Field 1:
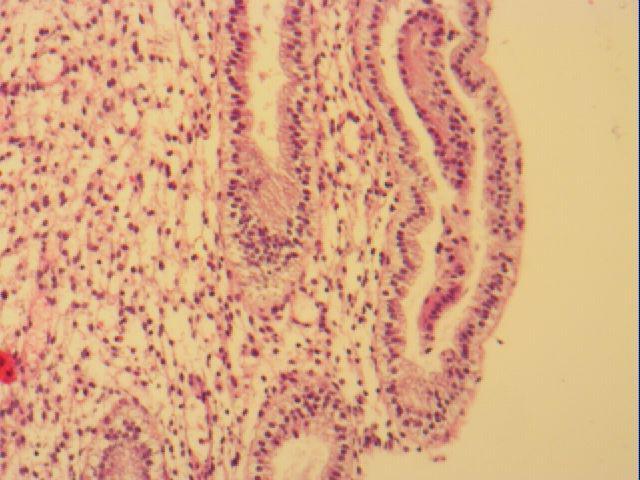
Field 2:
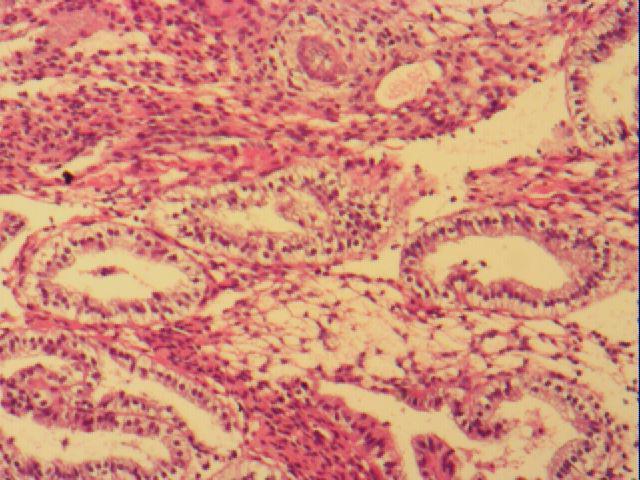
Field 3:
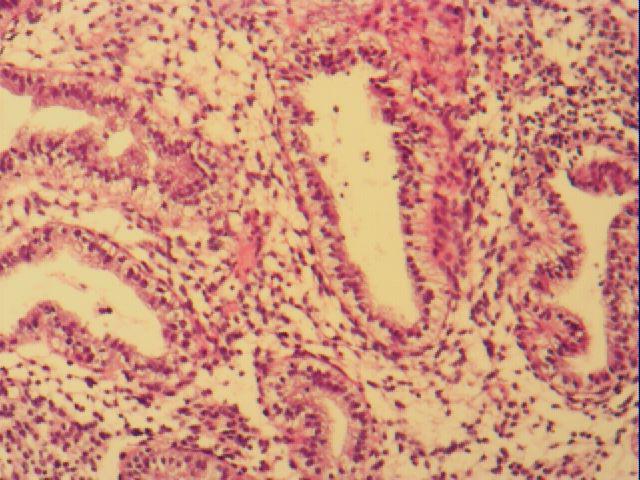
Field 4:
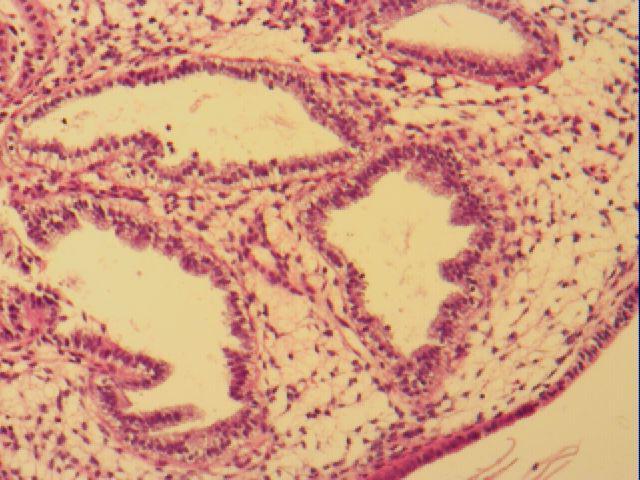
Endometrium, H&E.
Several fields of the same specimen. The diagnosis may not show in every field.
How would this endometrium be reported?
Secretory-phase endometrium.